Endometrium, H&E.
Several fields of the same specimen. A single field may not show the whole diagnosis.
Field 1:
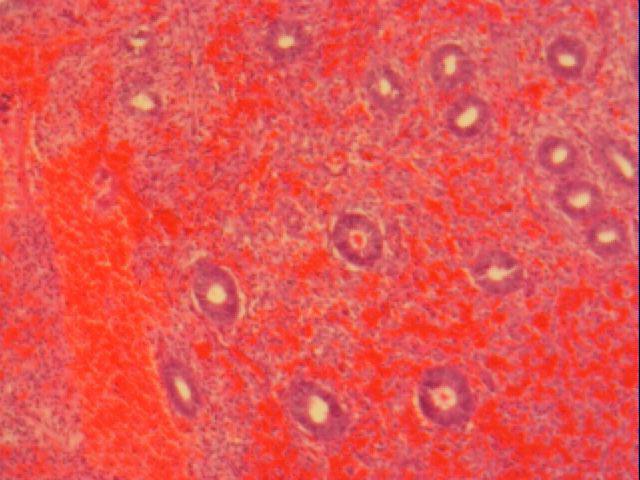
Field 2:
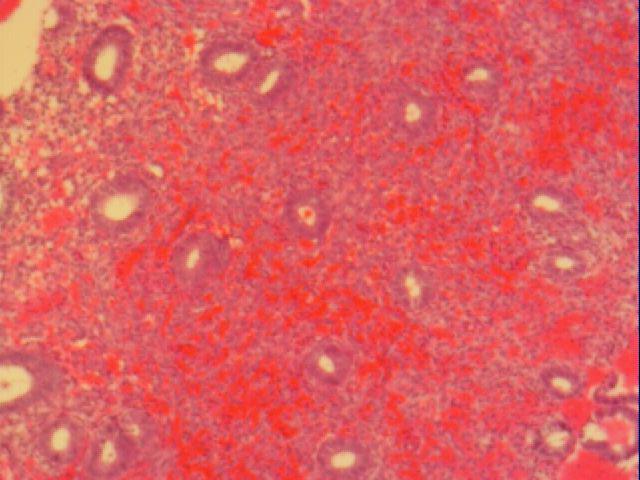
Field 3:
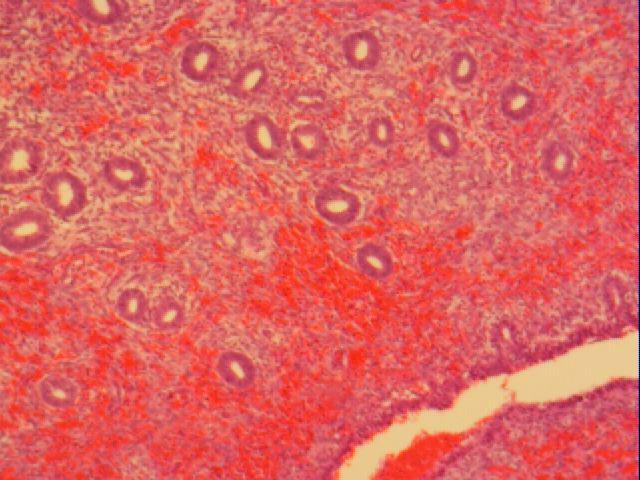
Appearances are of normal proliferative endometrium.